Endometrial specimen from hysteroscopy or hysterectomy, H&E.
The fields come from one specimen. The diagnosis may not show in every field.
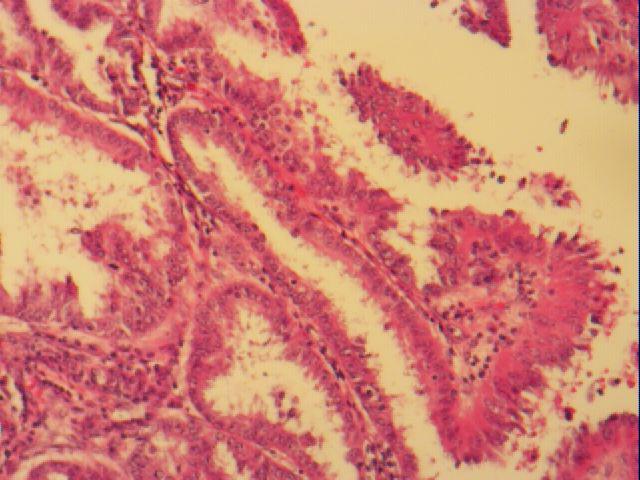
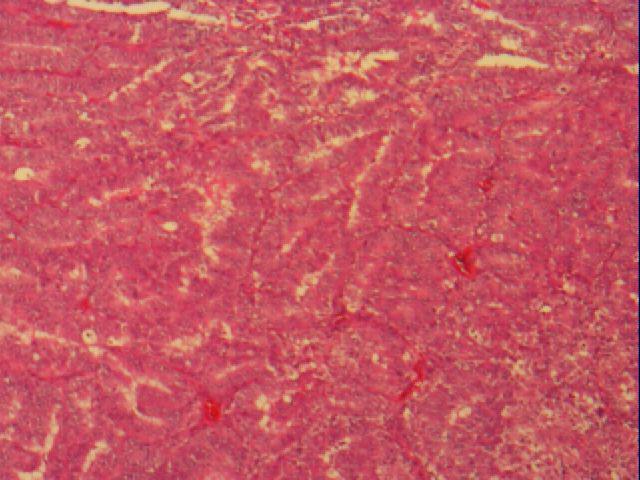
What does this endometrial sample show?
Adenocarcinoma of the endometrium.